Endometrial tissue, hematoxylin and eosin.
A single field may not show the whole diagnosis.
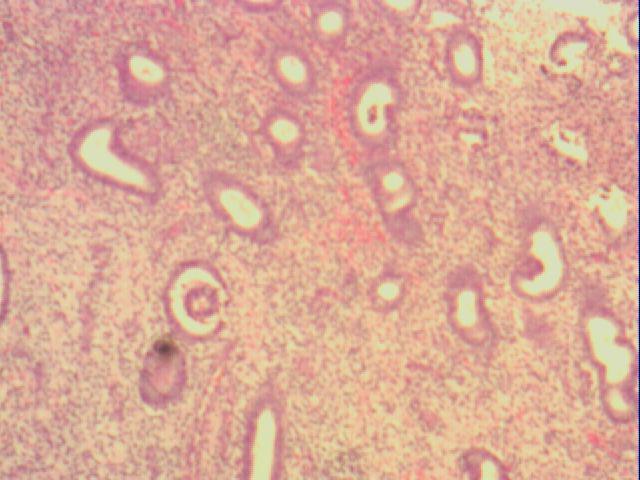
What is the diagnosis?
Benign endometrial polyp.